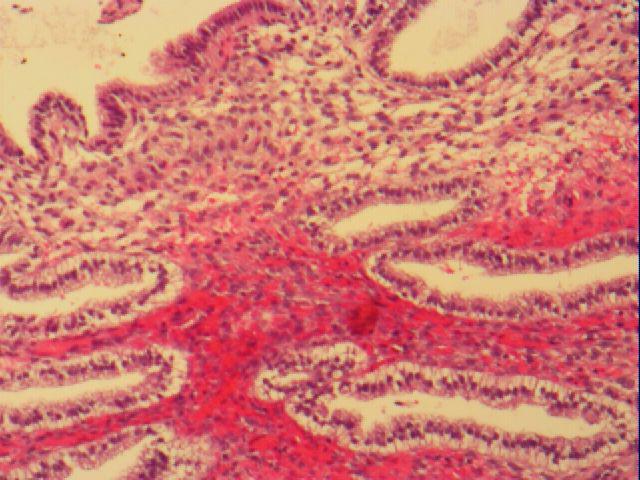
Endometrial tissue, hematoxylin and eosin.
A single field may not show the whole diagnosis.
The tissue shows secretory-phase endometrium.